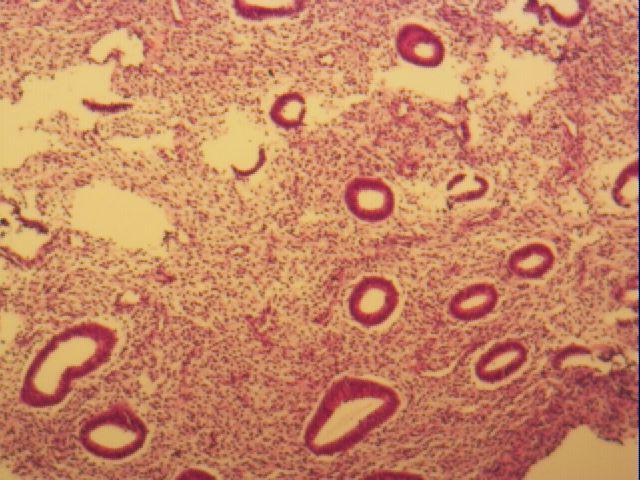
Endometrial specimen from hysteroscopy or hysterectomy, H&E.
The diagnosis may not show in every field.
The findings are those of normal proliferative endometrium.